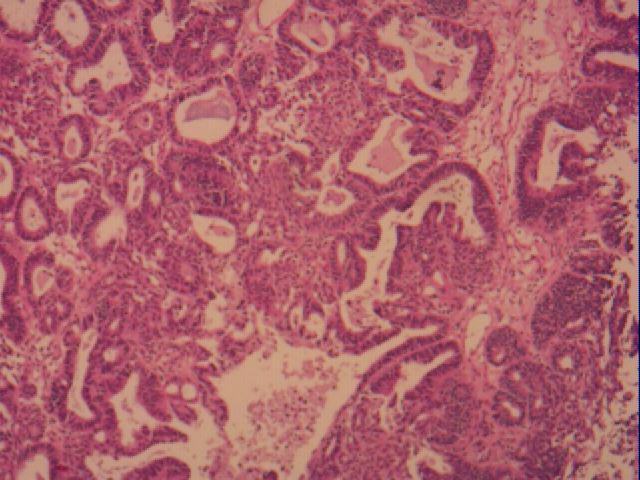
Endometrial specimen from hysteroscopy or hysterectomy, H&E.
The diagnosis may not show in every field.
The tissue shows adenocarcinoma of the endometrium.